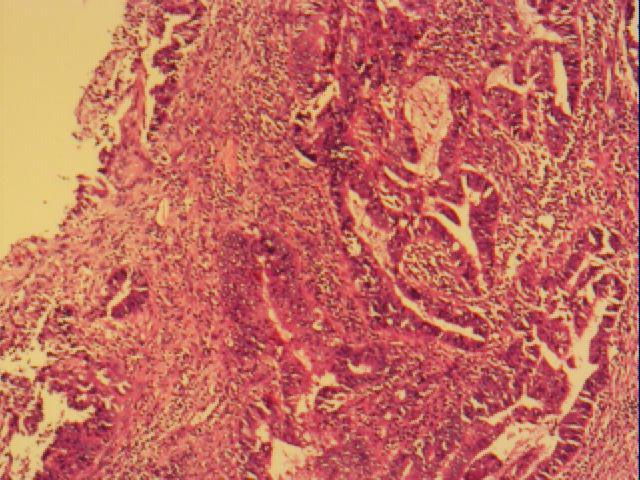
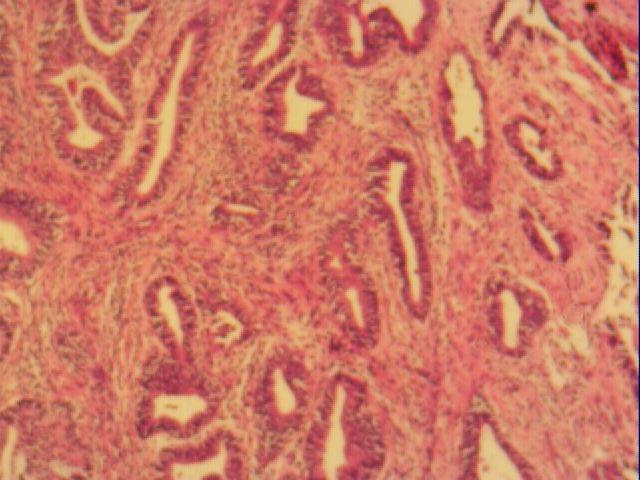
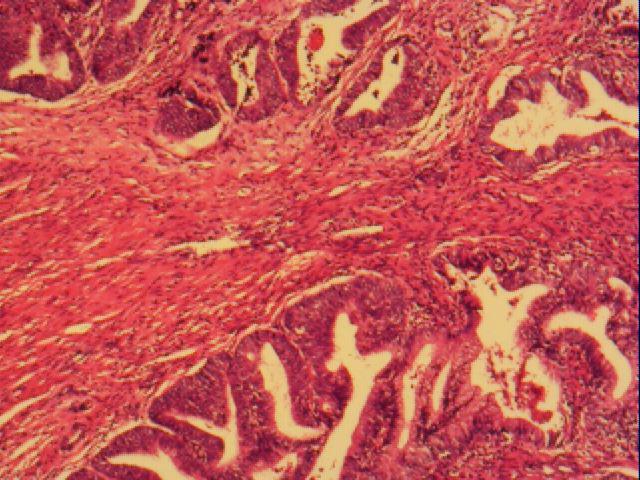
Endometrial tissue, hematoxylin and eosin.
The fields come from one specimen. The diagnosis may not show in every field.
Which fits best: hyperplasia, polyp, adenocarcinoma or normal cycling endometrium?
Adenocarcinoma.